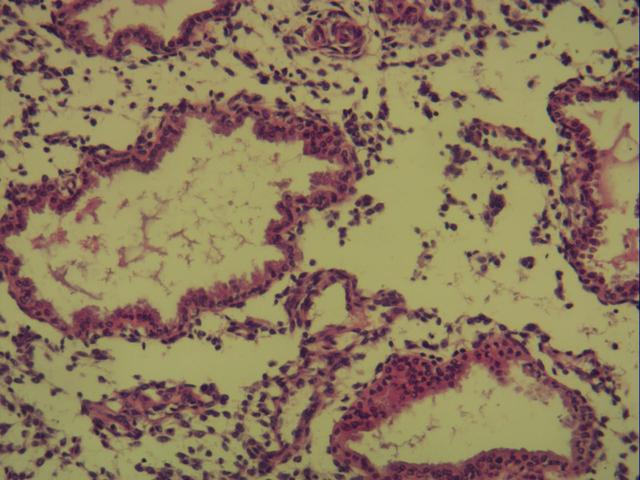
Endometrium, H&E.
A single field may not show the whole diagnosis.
Appearances are of secretory-phase endometrium.